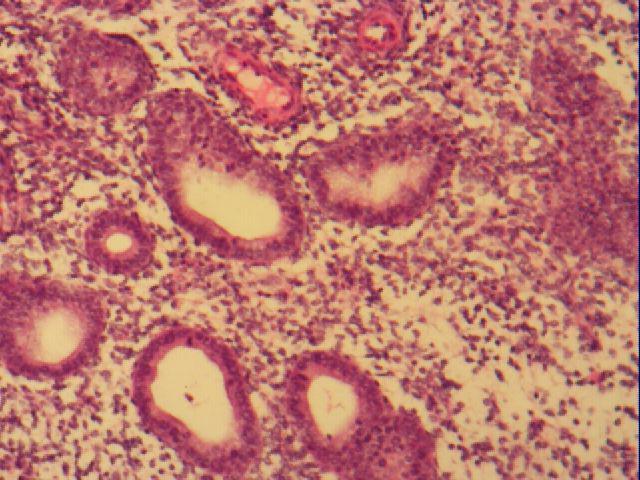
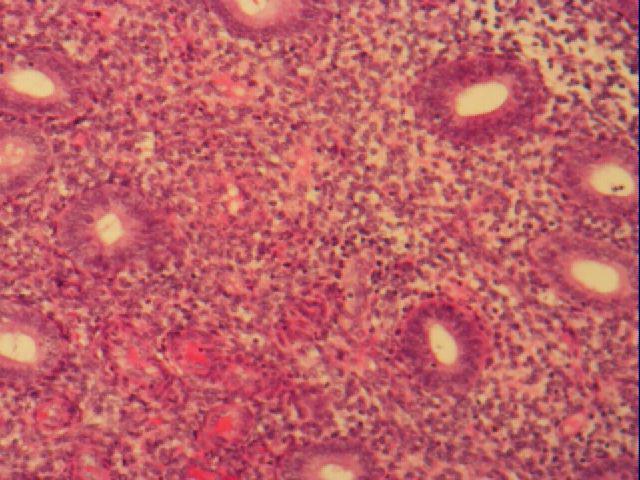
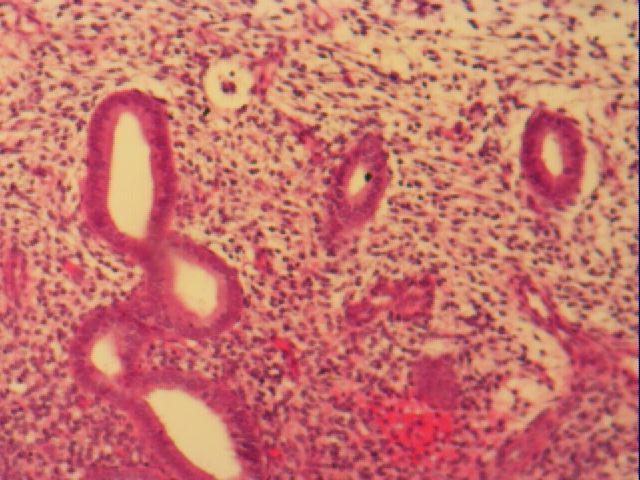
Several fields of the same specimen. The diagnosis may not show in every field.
Endometrial specimen from hysteroscopy or hysterectomy, H&E.
Impression: benign endometrial polyp.